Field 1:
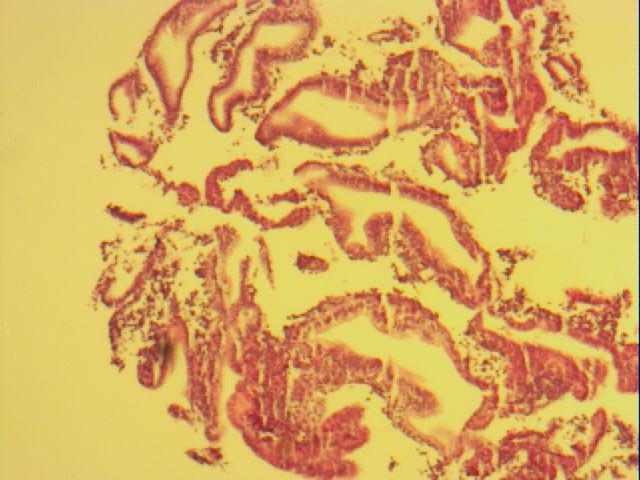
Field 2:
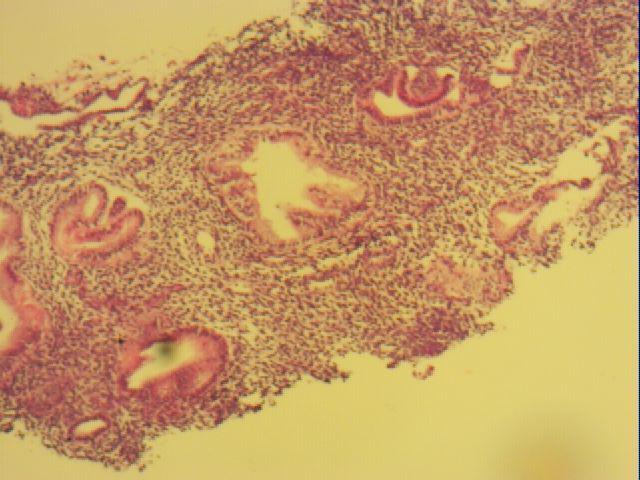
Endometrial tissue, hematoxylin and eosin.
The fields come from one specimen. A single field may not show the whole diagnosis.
Impression: normal endometrium, secretory (luteal) phase.